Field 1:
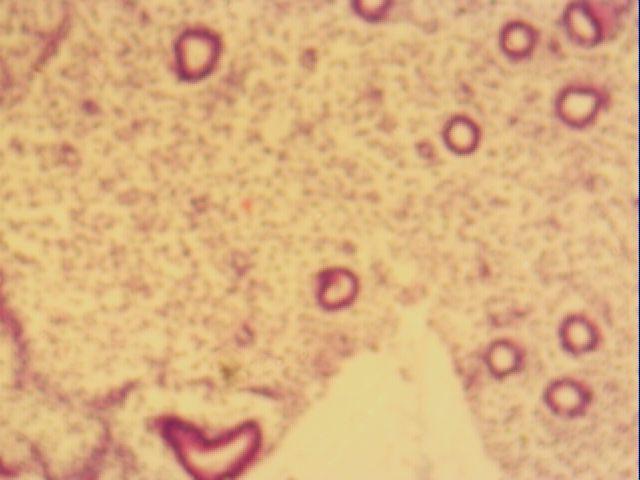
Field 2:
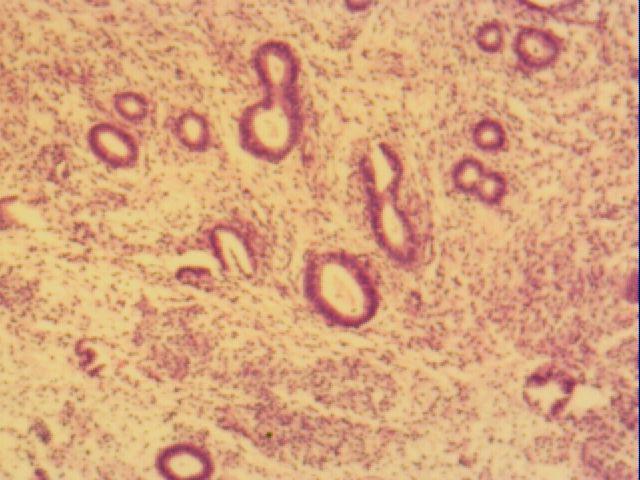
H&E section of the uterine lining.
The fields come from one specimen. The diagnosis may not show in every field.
Diagnosis: proliferative-phase endometrium.